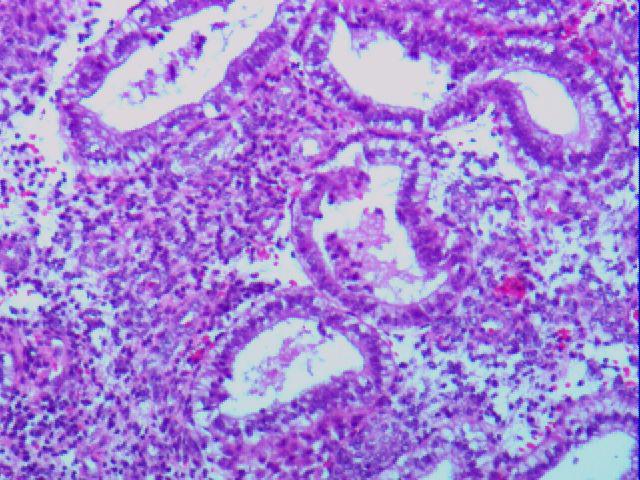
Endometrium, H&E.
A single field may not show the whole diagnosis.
Appearances are of normal secretory endometrium.